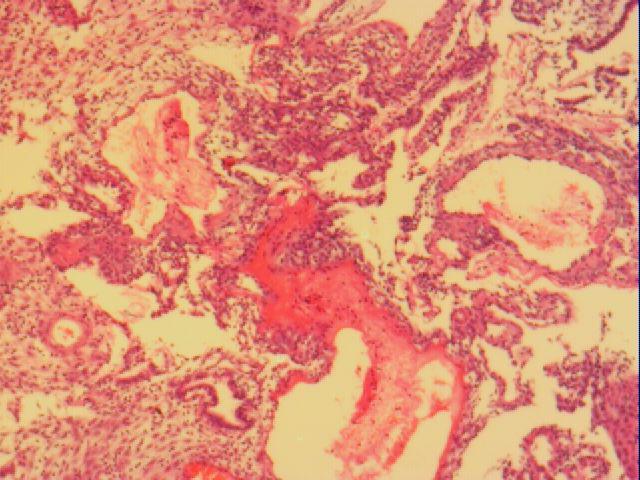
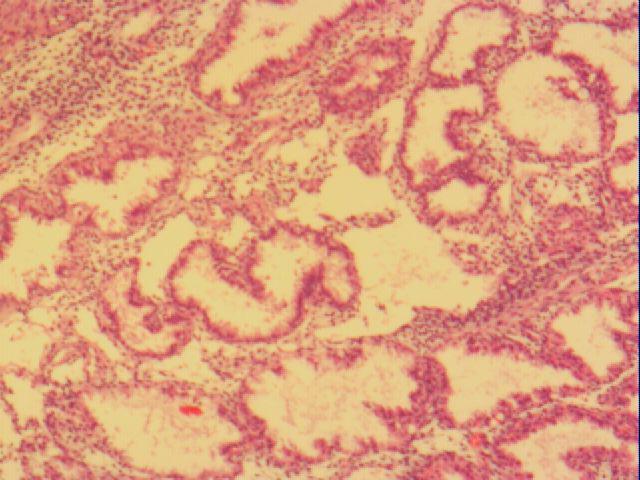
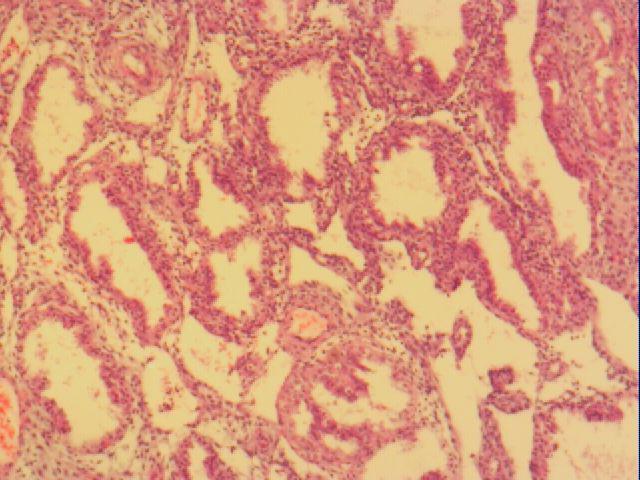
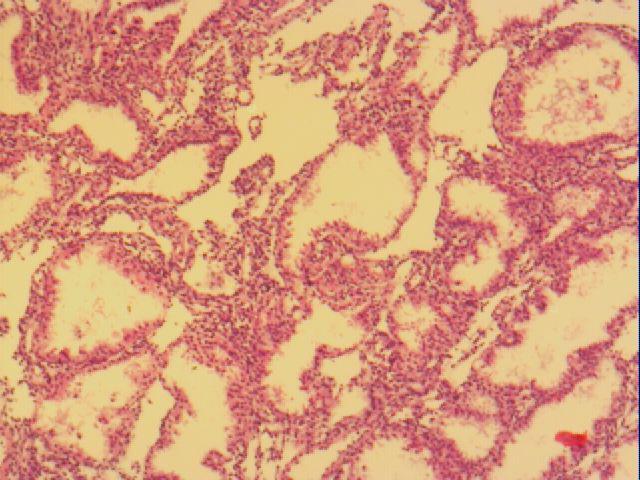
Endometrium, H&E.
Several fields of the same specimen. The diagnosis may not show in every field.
Diagnosis: normal endometrium, secretory (luteal) phase.